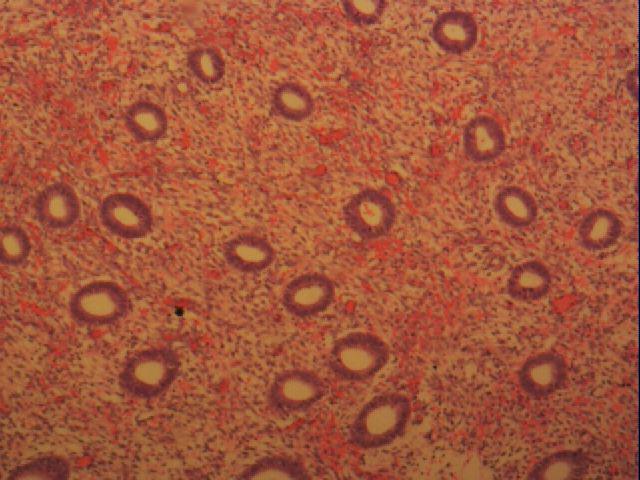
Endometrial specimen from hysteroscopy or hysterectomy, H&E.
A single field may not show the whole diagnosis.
The tissue shows normal endometrium, proliferative (follicular) phase.